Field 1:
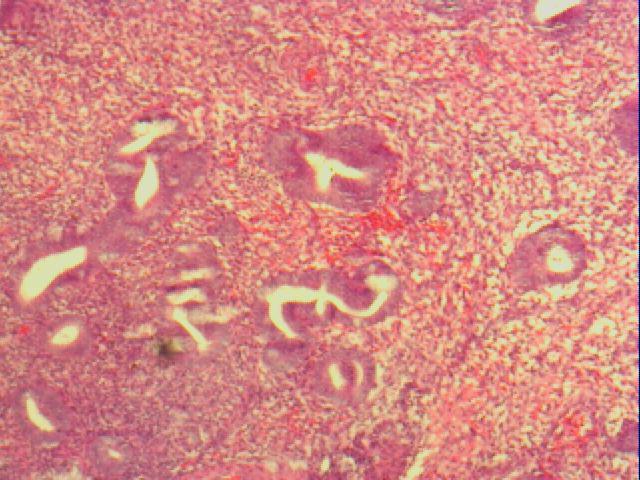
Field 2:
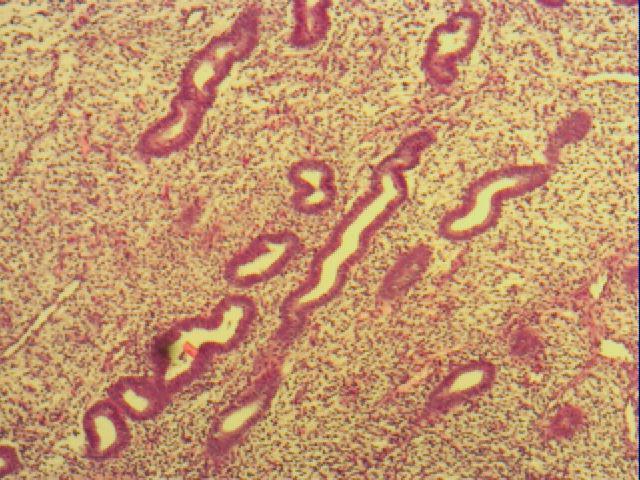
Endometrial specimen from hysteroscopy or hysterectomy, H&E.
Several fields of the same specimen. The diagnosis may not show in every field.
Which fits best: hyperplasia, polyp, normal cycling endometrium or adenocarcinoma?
Polyp.